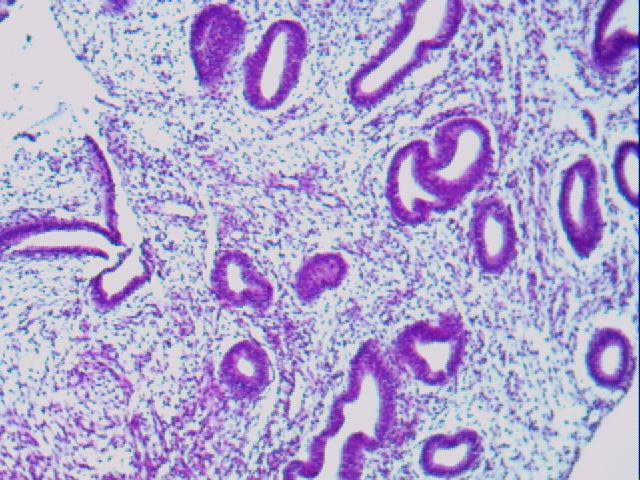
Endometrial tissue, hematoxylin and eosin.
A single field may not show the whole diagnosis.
Appearances are of normal proliferative endometrium.